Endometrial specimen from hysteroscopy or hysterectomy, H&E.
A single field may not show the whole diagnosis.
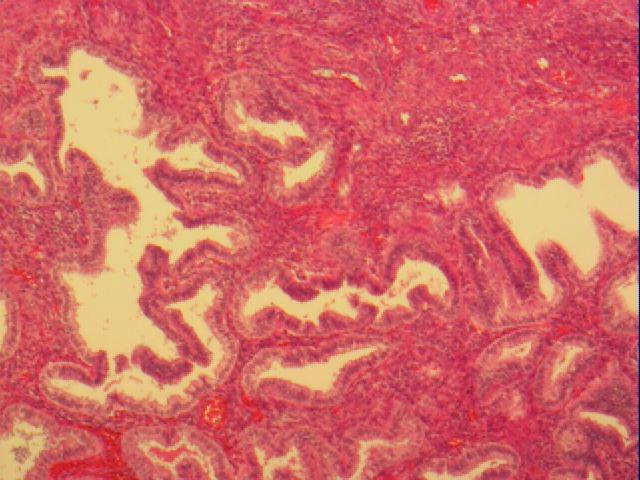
Appearances are of normal endometrium, secretory (luteal) phase.